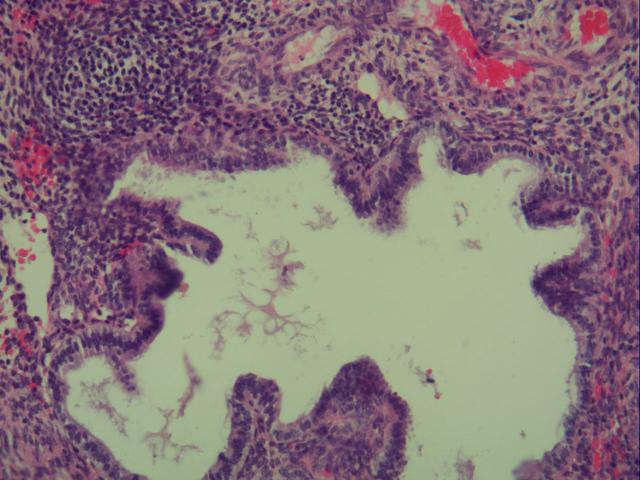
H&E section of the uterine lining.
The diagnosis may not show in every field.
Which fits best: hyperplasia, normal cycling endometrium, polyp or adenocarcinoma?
Normal cycling endometrium.
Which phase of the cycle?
Secretory.